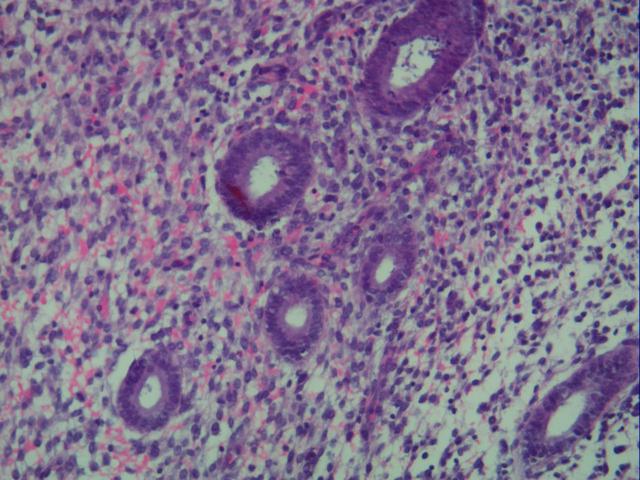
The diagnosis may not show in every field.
Endometrial tissue, hematoxylin and eosin.
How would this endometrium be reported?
Proliferative-phase endometrium.